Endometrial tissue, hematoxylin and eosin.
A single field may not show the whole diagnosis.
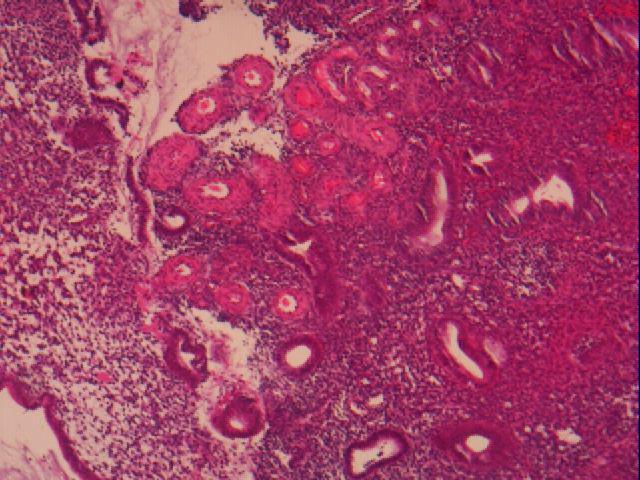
Impression: benign endometrial polyp.